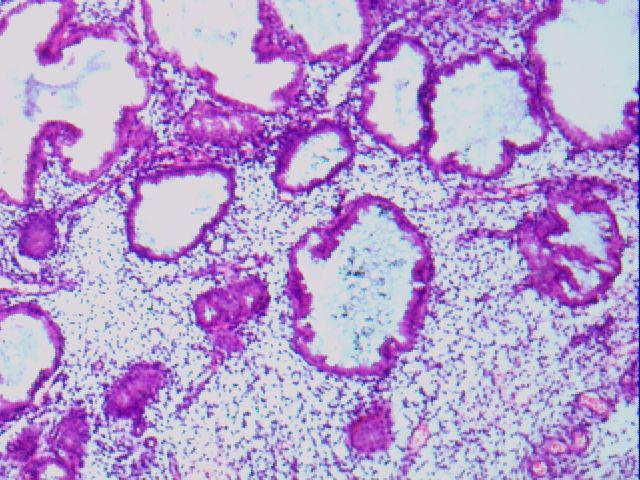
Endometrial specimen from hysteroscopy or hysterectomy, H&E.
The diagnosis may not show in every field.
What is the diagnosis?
Normal secretory endometrium.